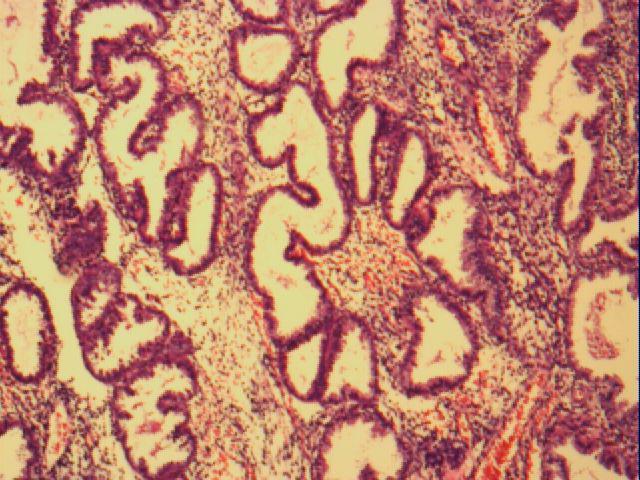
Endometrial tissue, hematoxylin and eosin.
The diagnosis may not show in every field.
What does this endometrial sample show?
Secretory-phase endometrium.